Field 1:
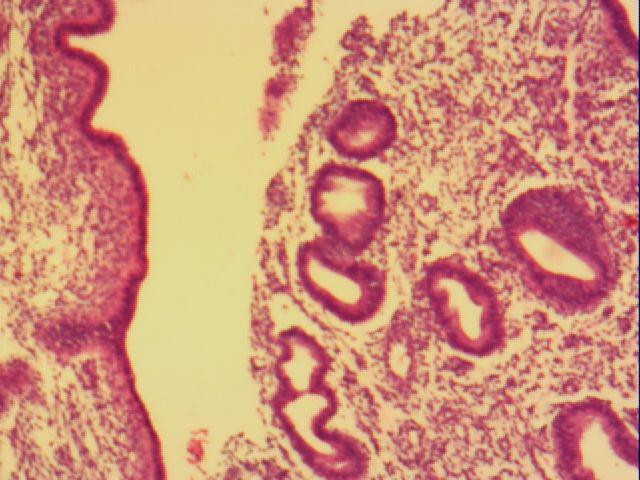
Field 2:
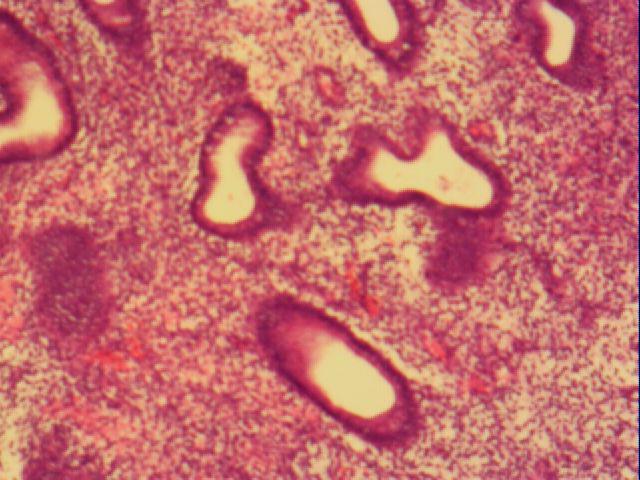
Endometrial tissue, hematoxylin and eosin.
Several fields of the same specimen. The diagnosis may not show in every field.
Impression: benign endometrial polyp.